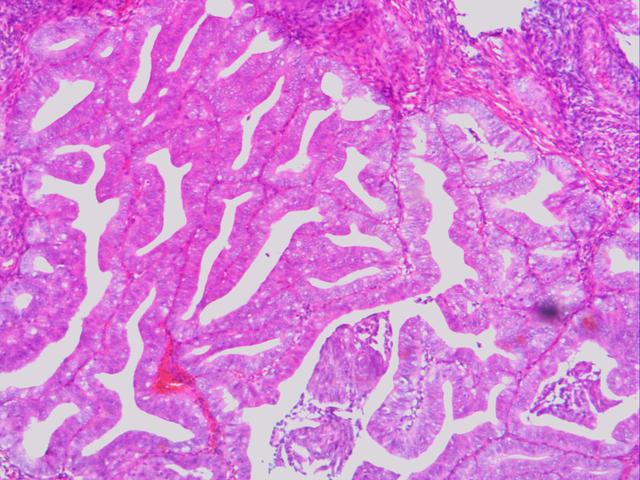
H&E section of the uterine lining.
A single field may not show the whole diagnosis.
Diagnosis: adenocarcinoma of the endometrium.